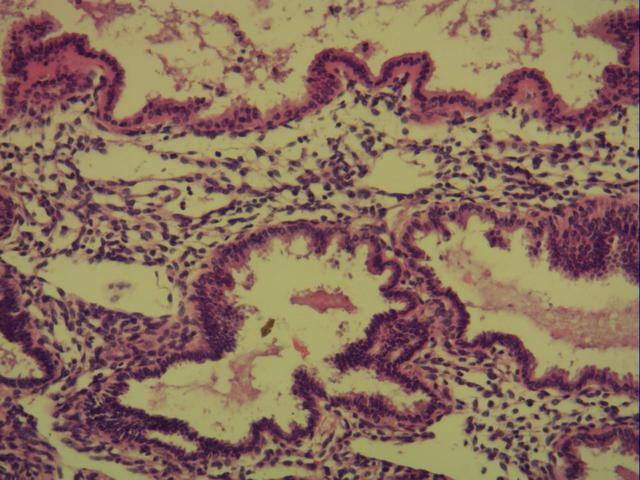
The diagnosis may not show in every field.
Endometrial tissue, hematoxylin and eosin.
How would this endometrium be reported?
Normal endometrium, secretory (luteal) phase.